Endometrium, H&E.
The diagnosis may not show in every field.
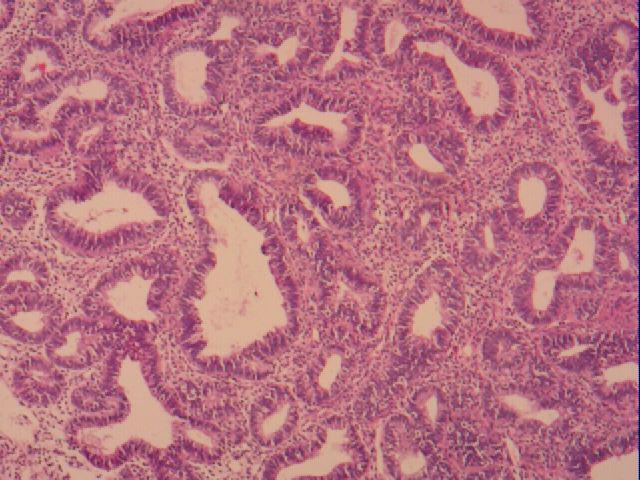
The findings are those of complex endometrial hyperplasia.